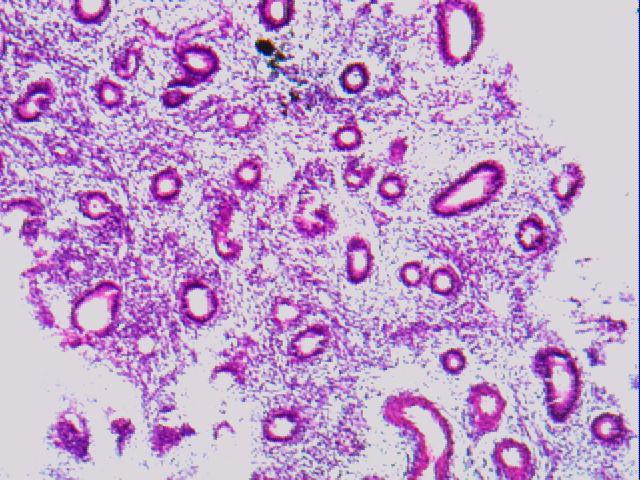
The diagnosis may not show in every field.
Endometrial tissue, hematoxylin and eosin.
Appearances are of proliferative-phase endometrium.